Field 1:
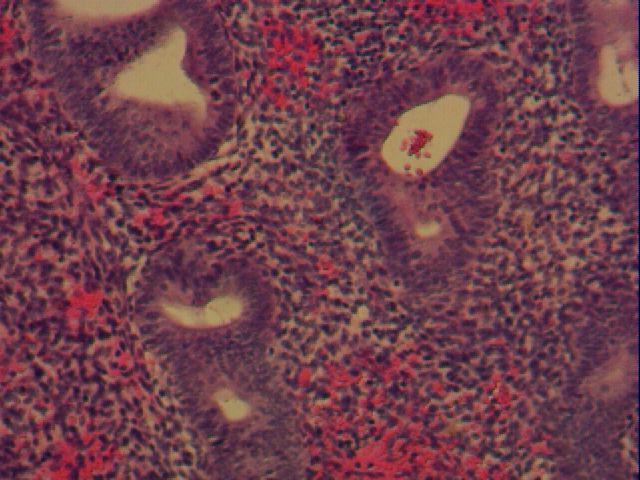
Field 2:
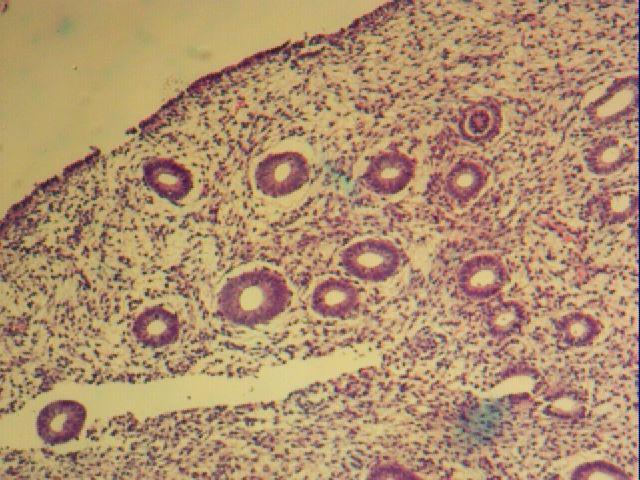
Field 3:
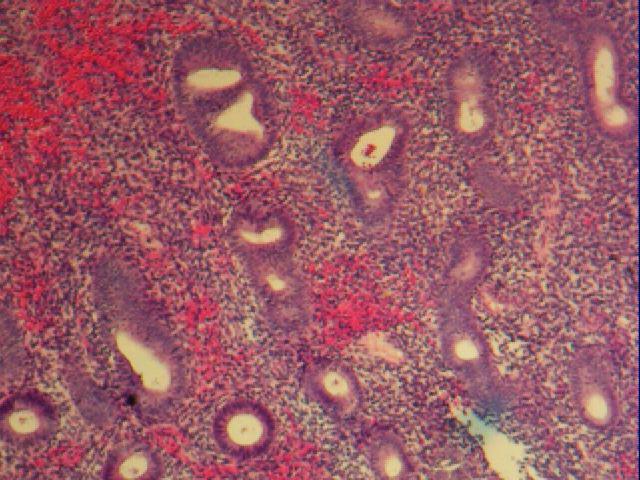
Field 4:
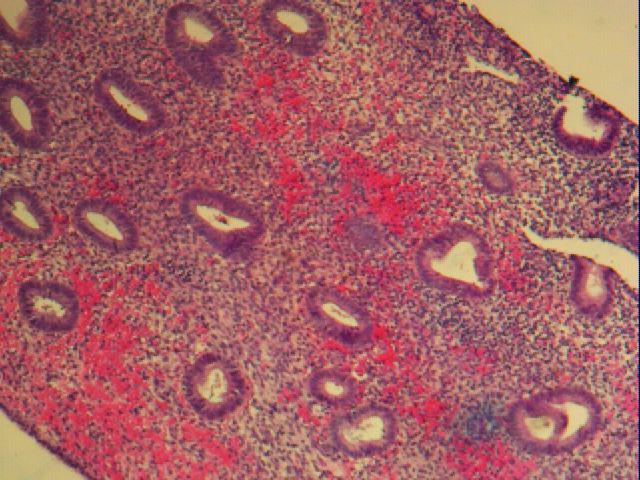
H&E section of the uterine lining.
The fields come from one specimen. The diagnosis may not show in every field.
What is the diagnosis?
Normal proliferative endometrium.